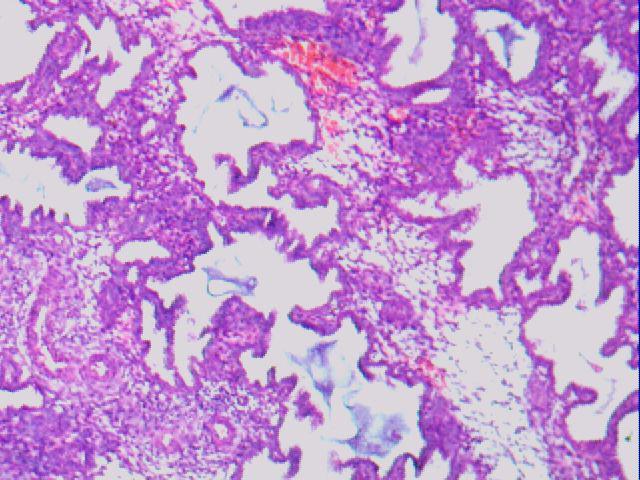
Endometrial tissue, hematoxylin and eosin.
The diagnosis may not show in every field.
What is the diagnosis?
Normal endometrium, secretory (luteal) phase.